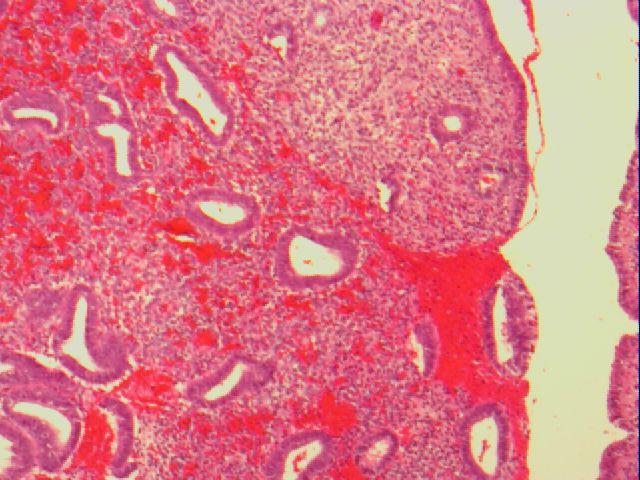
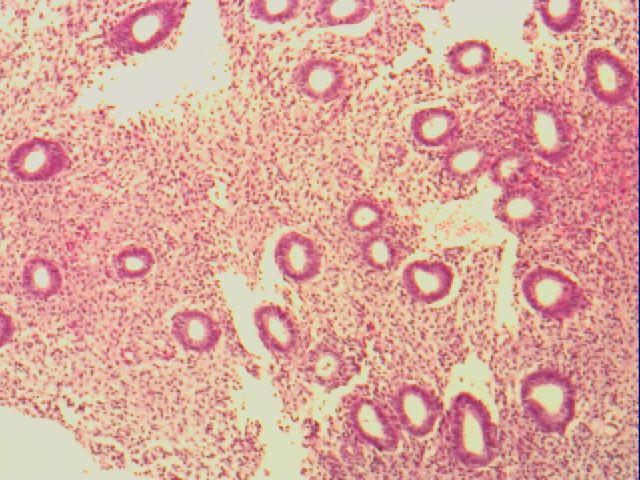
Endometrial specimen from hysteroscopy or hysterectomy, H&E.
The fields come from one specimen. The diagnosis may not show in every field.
The tissue shows normal endometrium, proliferative (follicular) phase.